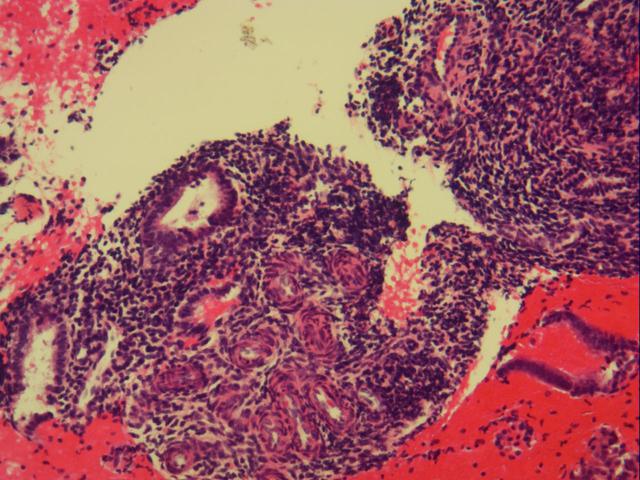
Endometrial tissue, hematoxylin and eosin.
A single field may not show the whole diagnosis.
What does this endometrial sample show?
Benign endometrial polyp.